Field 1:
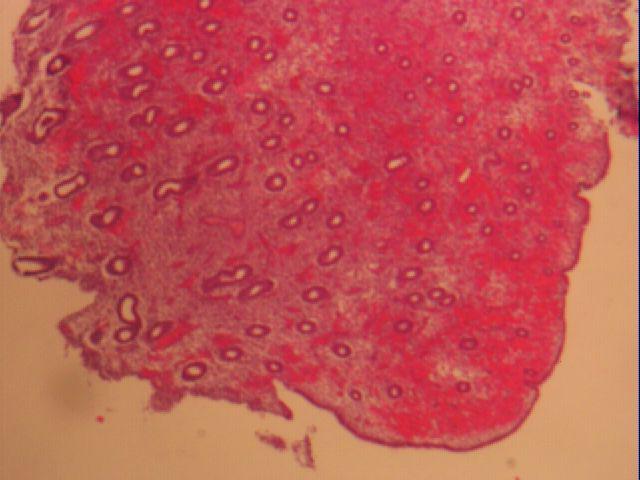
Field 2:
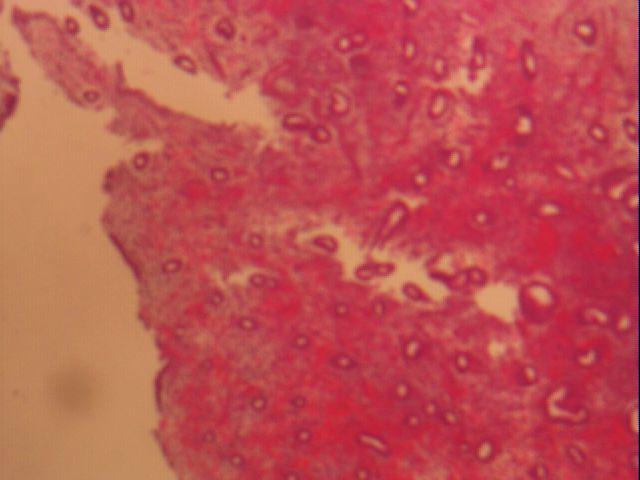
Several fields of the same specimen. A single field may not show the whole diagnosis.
Endometrial specimen from hysteroscopy or hysterectomy, H&E.
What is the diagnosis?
Benign endometrial polyp.